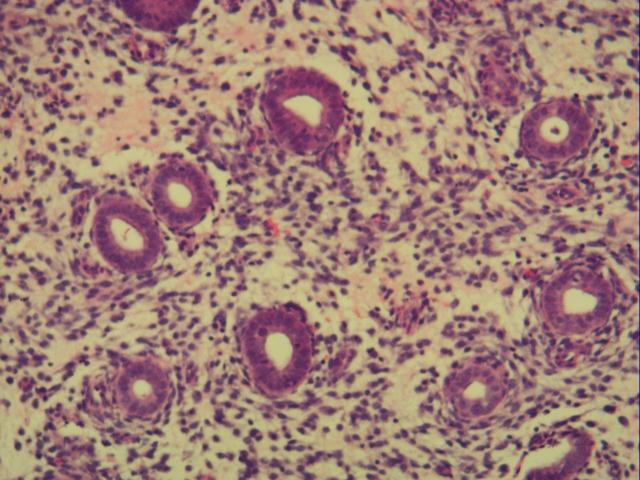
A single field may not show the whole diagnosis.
H&E section of the uterine lining.
Diagnosis: normal proliferative endometrium.